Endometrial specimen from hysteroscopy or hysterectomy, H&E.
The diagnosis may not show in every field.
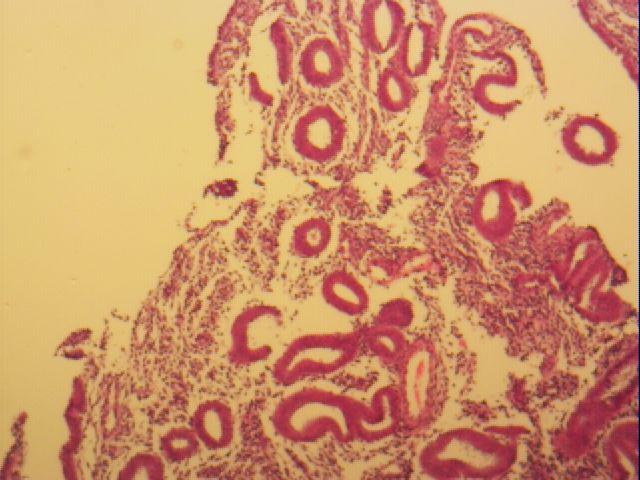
Diagnosis: proliferative-phase endometrium.